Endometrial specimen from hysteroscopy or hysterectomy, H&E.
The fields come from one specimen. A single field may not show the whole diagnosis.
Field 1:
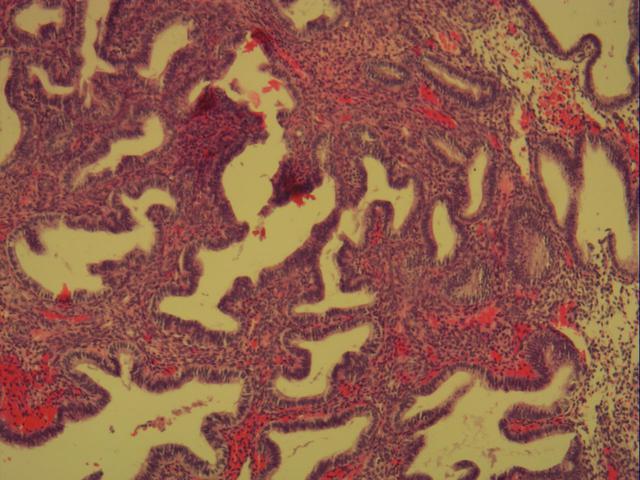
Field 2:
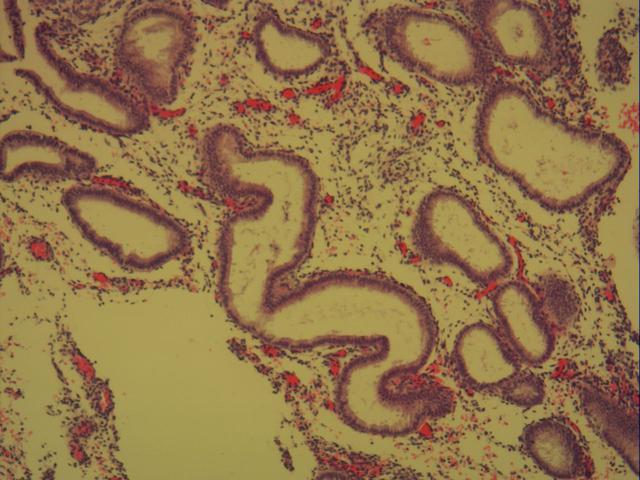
Impression: normal secretory endometrium.